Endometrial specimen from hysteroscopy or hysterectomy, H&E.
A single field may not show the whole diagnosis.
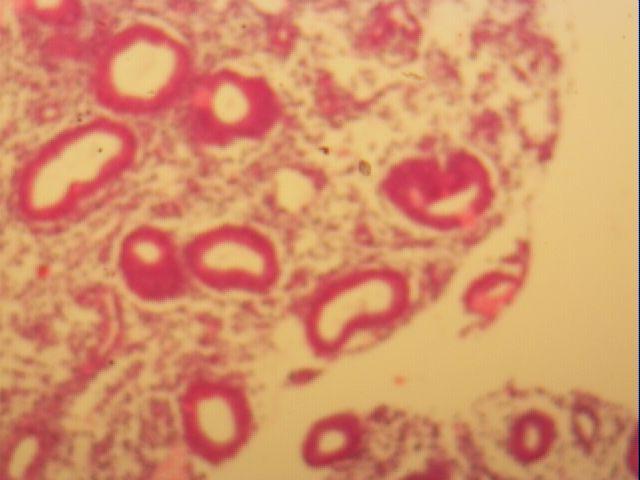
Diagnosis: normal endometrium, proliferative (follicular) phase.